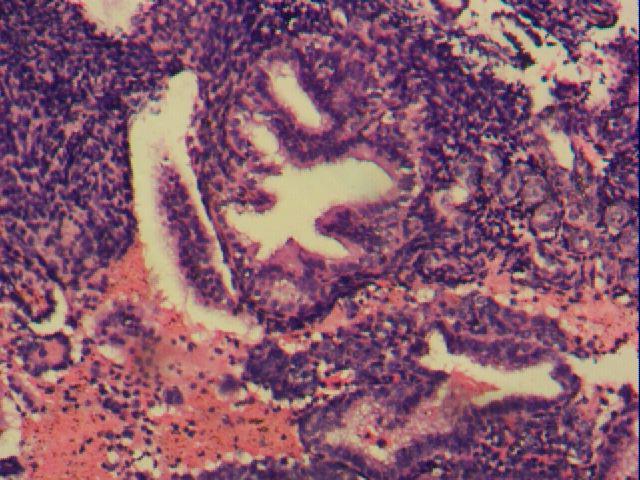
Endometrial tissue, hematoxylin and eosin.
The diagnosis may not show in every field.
Diagnosis: menstrual endometrium.